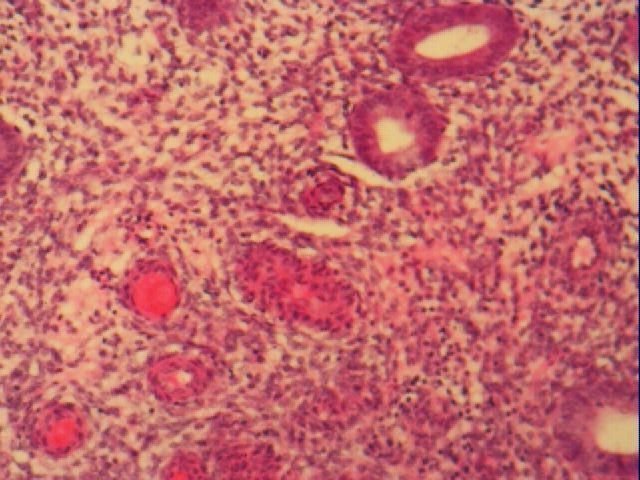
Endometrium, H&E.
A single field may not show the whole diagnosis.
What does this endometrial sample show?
Endometrial polyp.